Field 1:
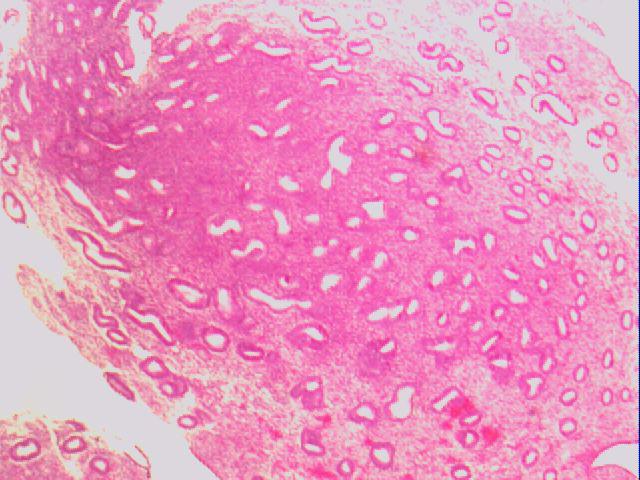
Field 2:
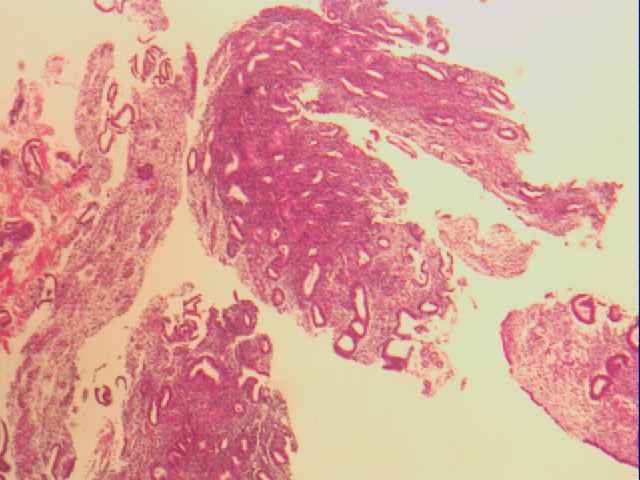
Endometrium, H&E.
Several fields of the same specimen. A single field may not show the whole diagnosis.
Impression: benign endometrial polyp.